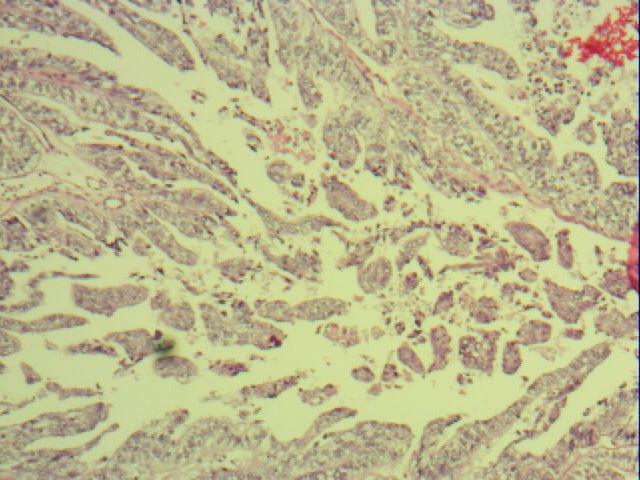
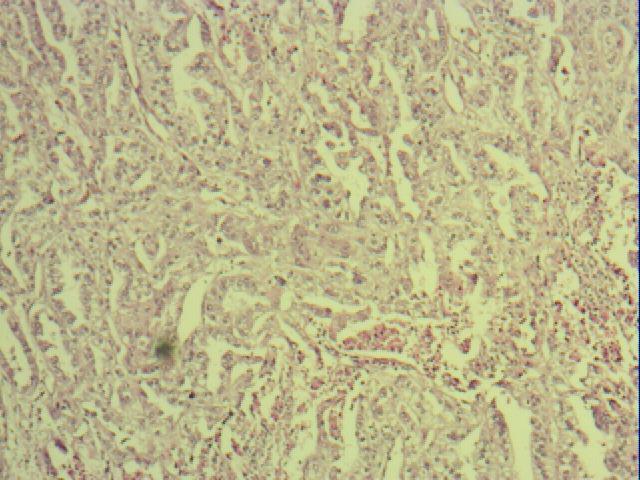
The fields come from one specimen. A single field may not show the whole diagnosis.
Endometrium, H&E.
Impression: adenocarcinoma of the endometrium.